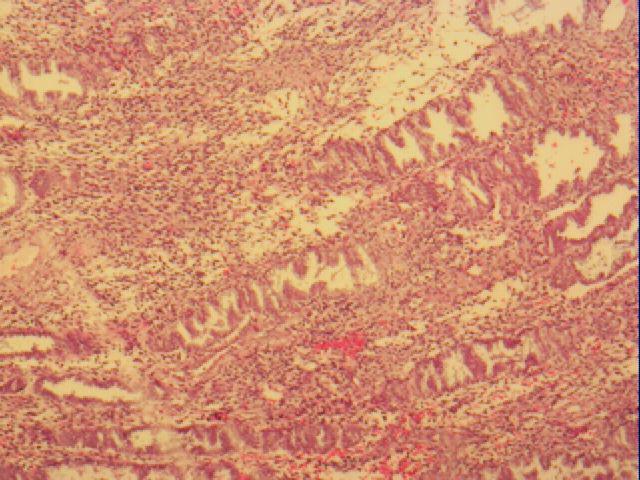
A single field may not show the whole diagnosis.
Endometrium, H&E.
Diagnosis: secretory-phase endometrium.